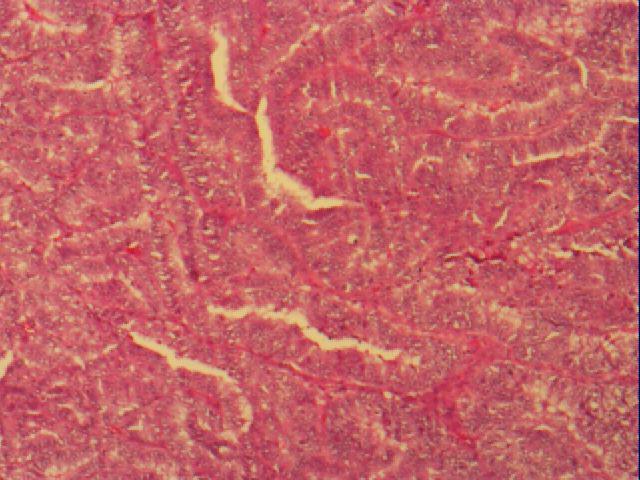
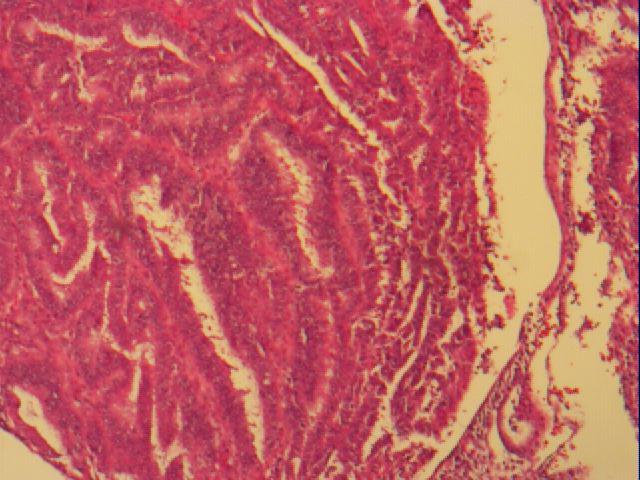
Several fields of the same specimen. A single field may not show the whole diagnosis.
H&E section of the uterine lining.
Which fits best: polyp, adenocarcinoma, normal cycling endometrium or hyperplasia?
Adenocarcinoma.